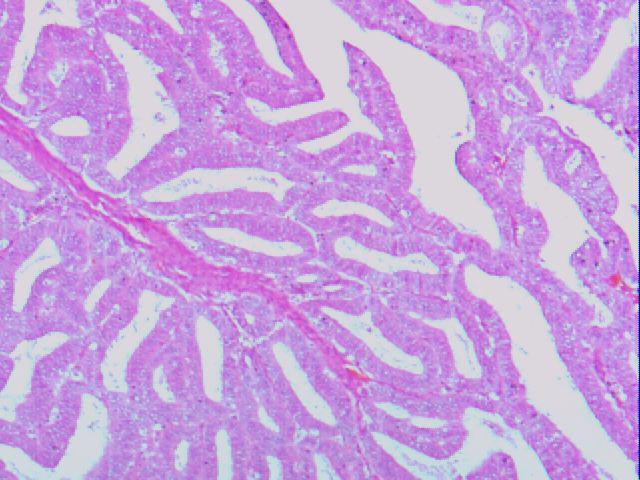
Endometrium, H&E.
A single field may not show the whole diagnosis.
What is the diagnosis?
Adenocarcinoma of the endometrium.